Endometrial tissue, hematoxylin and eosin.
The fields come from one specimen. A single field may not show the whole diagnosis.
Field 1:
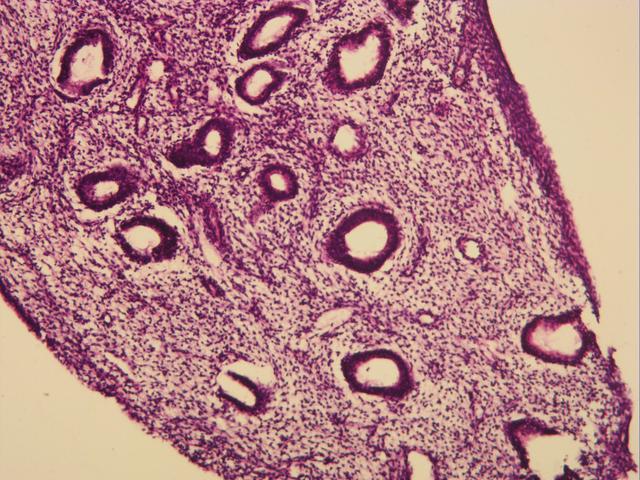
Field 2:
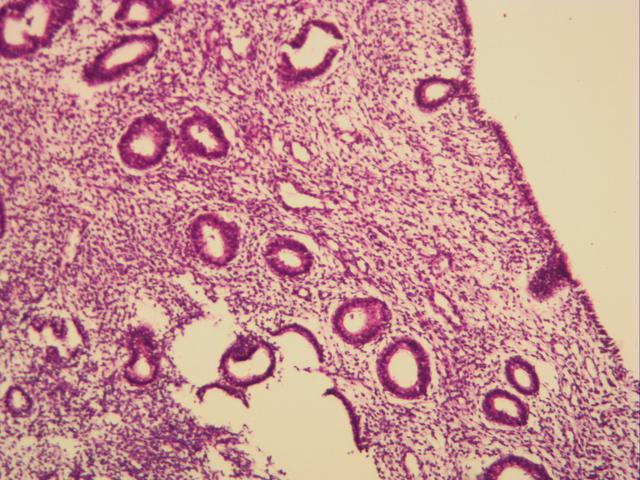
The tissue shows normal endometrium, proliferative (follicular) phase.